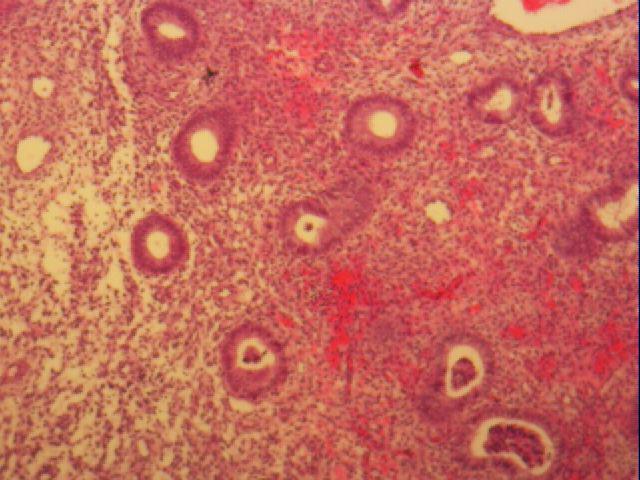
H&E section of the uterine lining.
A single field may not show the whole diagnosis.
The tissue shows normal proliferative endometrium.